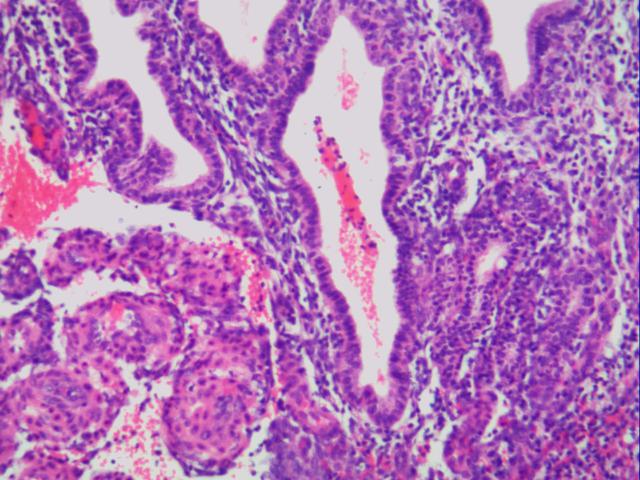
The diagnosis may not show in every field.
Endometrial specimen from hysteroscopy or hysterectomy, H&E.
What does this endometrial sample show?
Endometrial polyp.